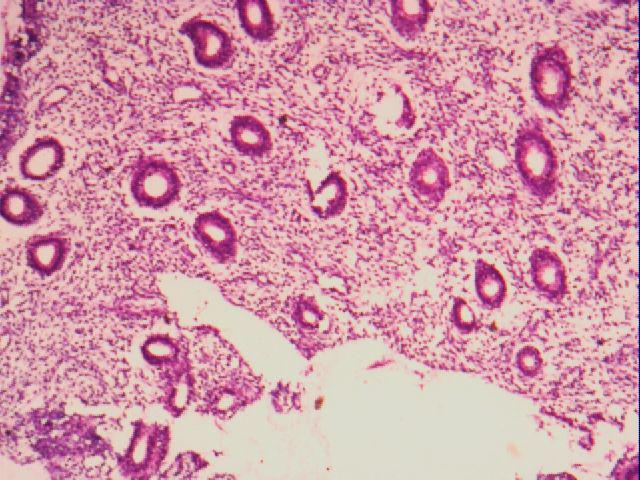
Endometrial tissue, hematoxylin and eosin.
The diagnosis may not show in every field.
The findings are those of normal proliferative endometrium.